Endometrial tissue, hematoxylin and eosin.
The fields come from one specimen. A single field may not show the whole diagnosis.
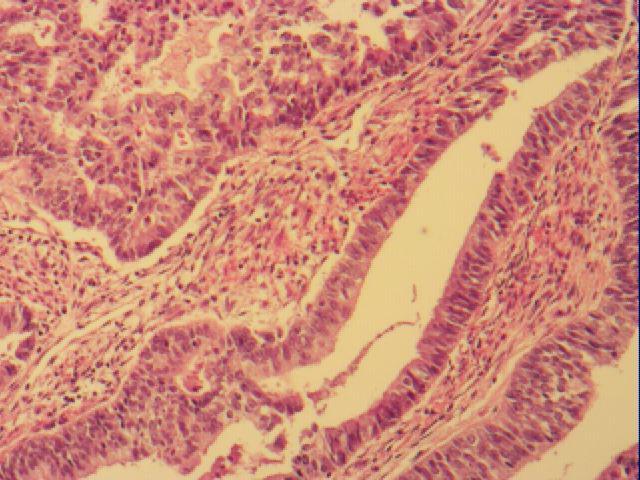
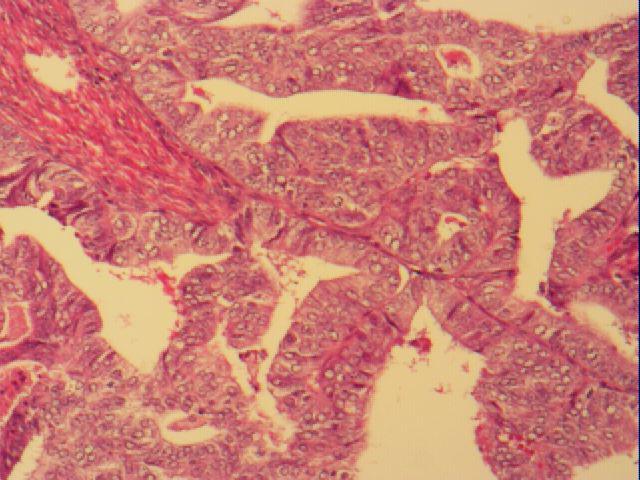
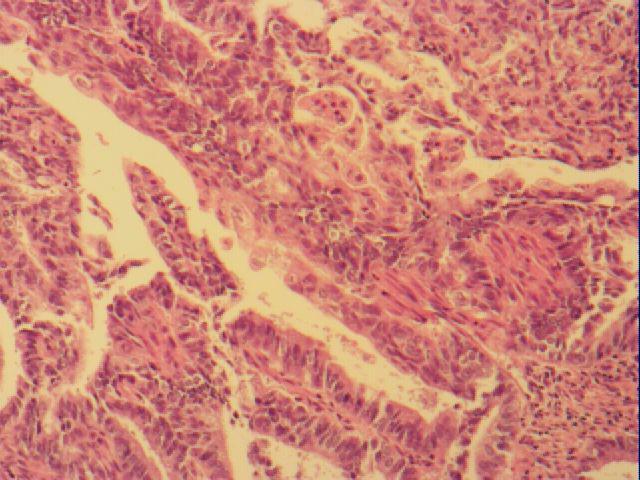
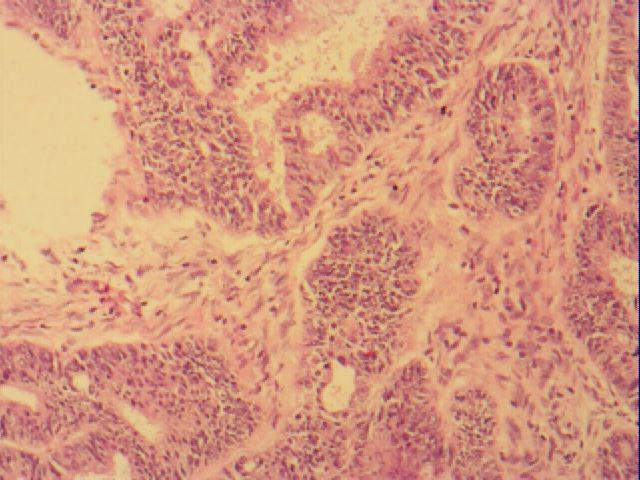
Impression: adenocarcinoma of the endometrium.